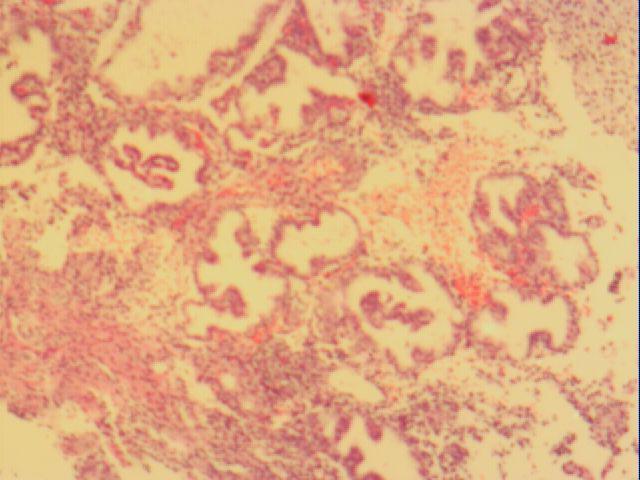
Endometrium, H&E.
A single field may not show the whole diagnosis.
Impression: normal endometrium, secretory (luteal) phase.